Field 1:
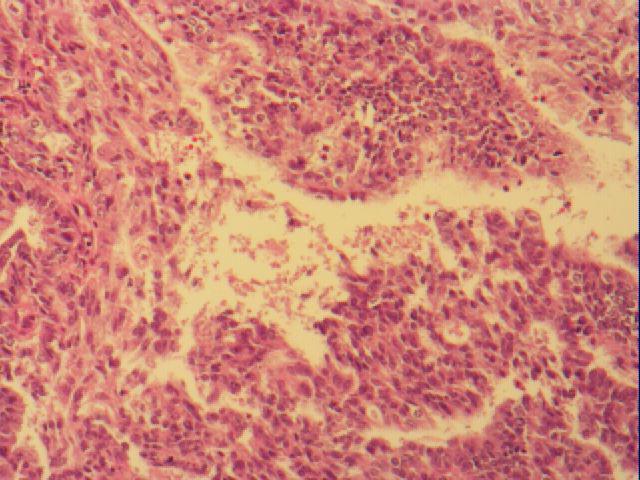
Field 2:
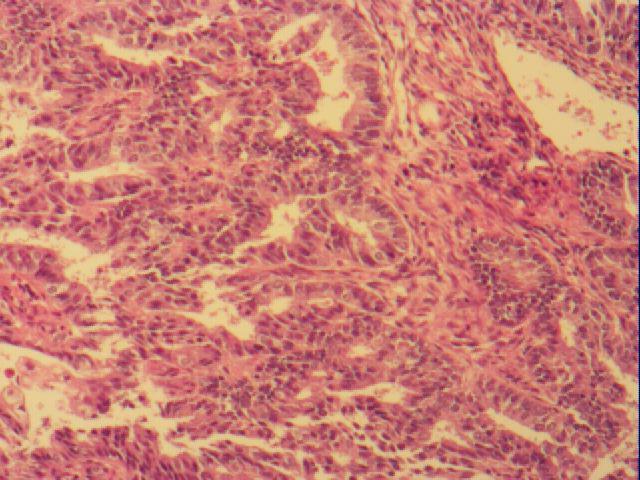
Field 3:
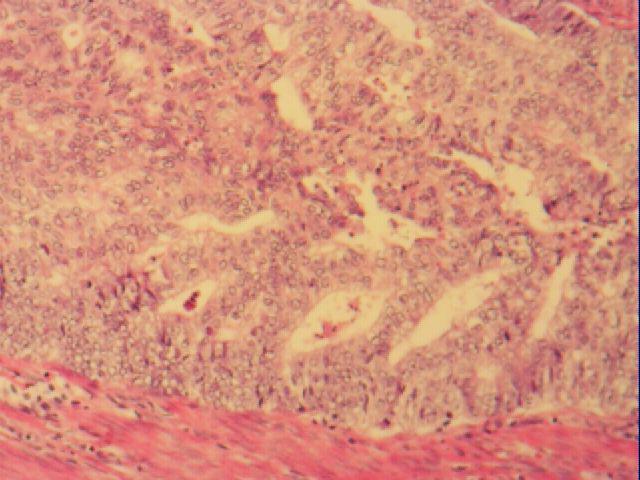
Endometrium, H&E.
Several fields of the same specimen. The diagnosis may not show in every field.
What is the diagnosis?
Adenocarcinoma of the endometrium.